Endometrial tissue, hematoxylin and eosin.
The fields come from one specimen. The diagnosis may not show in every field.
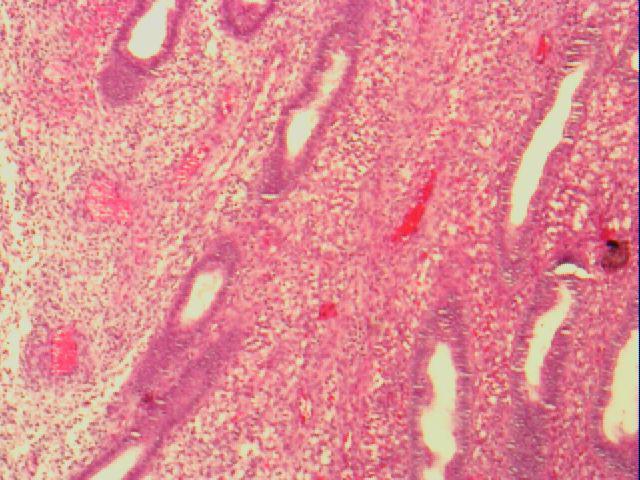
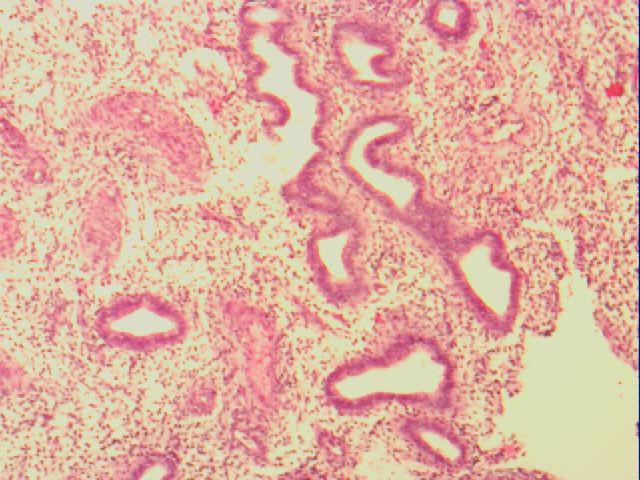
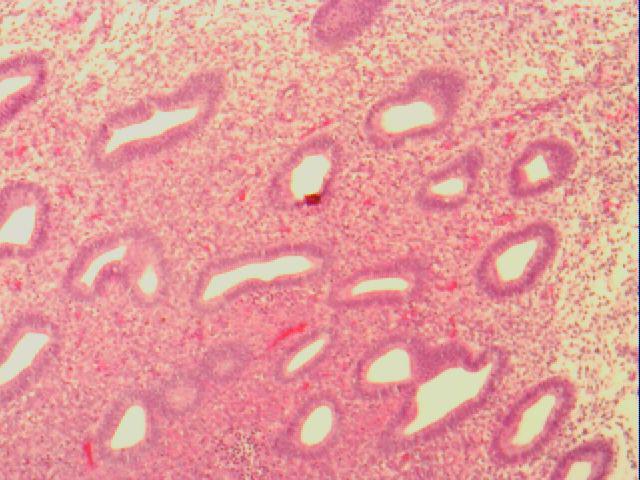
Impression: benign endometrial polyp.